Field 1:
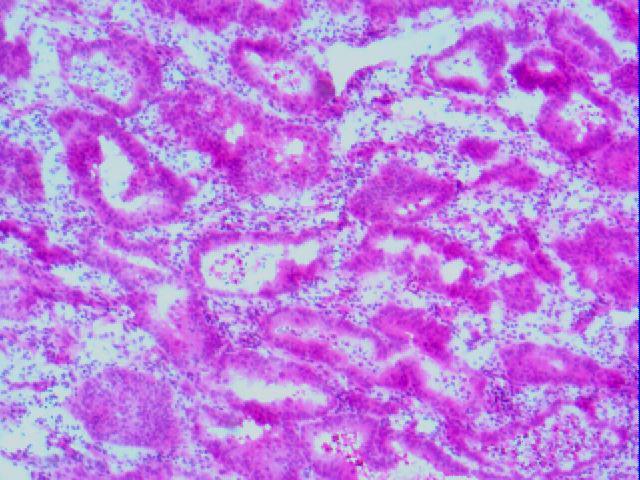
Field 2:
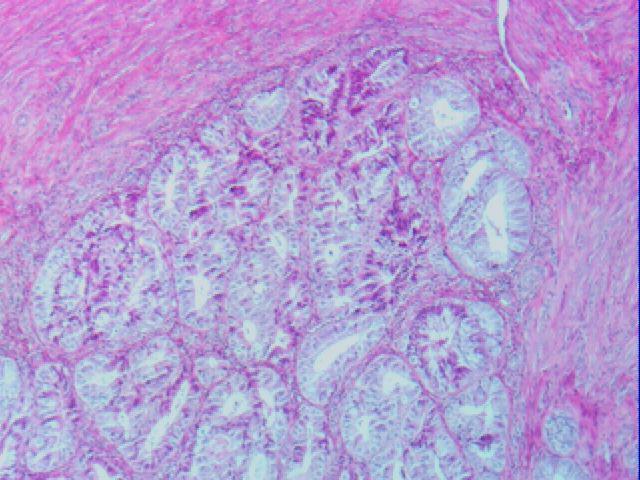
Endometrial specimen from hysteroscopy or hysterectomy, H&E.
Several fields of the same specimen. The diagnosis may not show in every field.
Appearances are of endometrial hyperplasia, complex pattern.